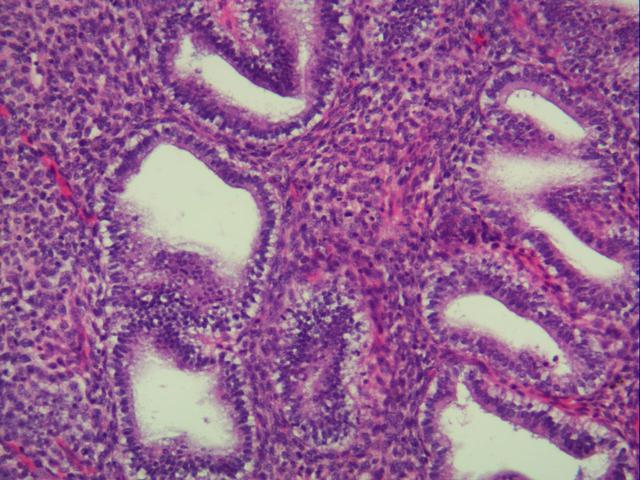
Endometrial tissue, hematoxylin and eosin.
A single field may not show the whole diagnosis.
Impression: normal secretory endometrium.